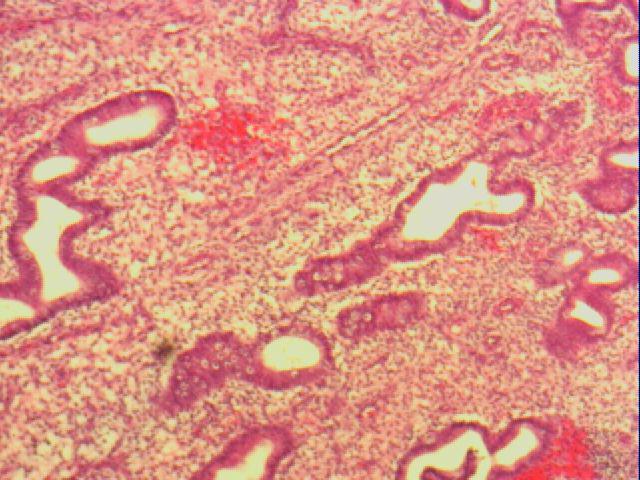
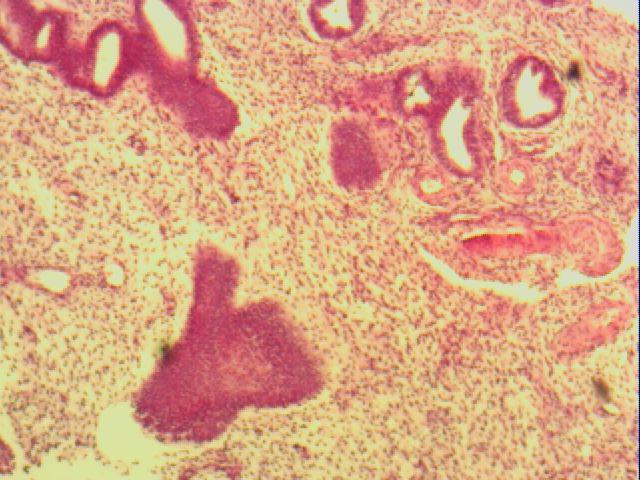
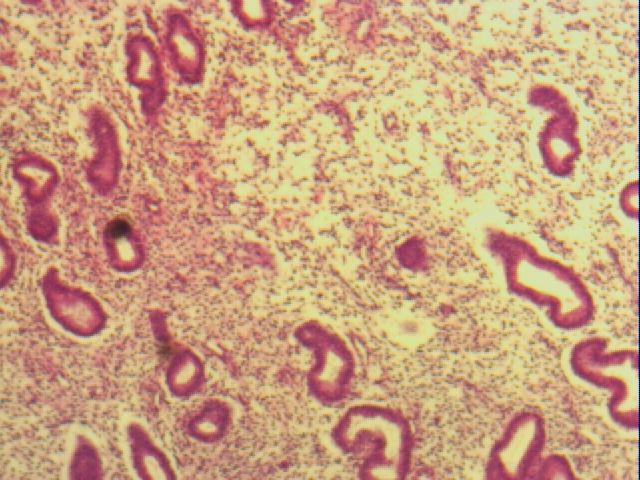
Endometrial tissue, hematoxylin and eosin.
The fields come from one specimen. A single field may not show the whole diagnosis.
Diagnosis: benign endometrial polyp.